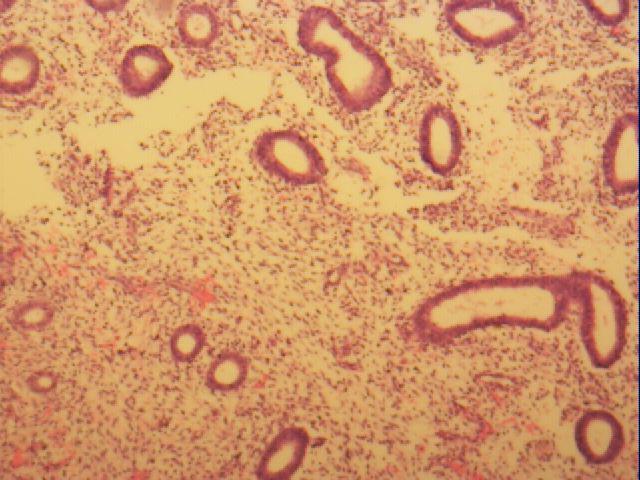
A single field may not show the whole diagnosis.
Endometrium, H&E.
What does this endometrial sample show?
Normal endometrium, proliferative (follicular) phase.